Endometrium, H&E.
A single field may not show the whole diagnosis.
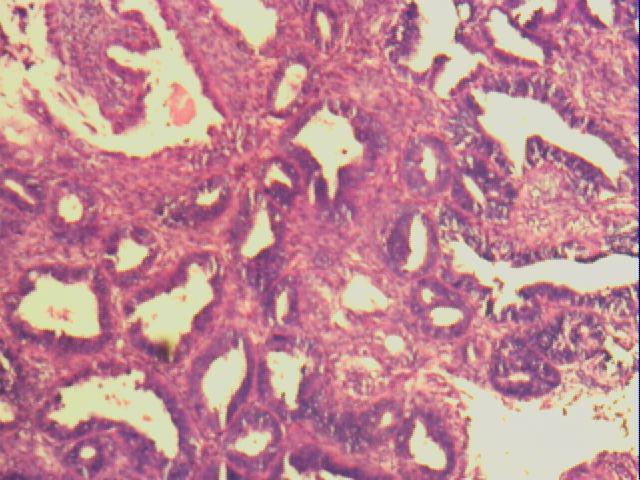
The tissue shows endometrial hyperplasia, complex pattern.